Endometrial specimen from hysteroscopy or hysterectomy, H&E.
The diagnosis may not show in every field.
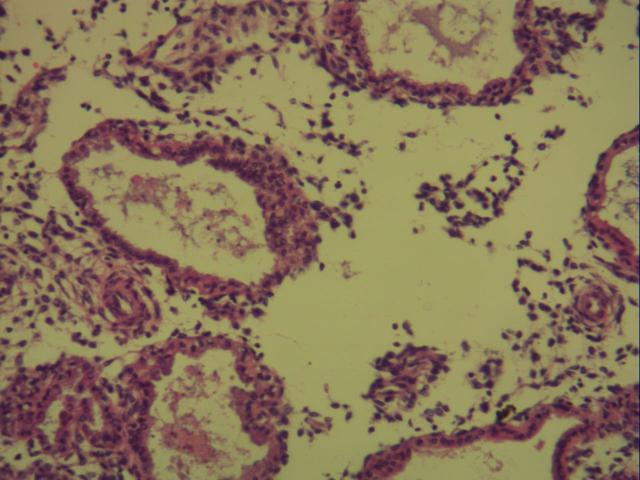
The findings are those of normal secretory endometrium.